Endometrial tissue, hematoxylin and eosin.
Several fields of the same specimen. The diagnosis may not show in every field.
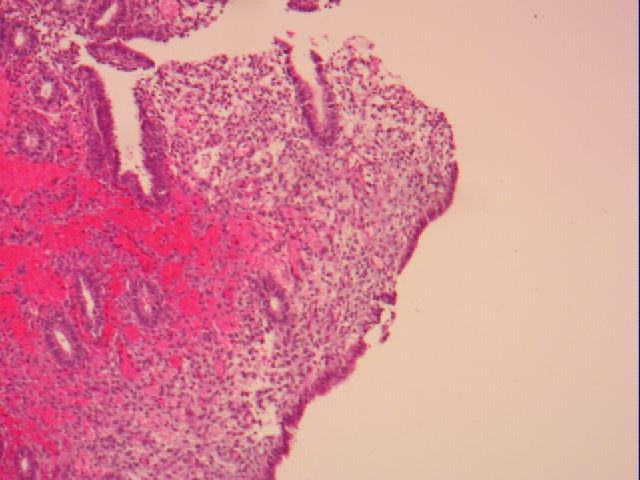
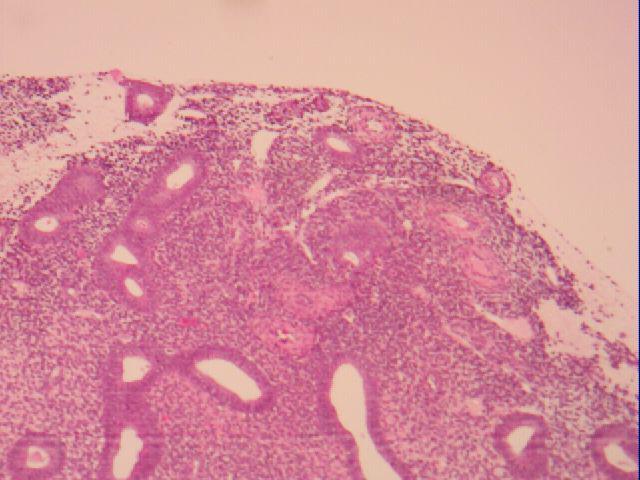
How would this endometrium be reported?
Benign endometrial polyp.